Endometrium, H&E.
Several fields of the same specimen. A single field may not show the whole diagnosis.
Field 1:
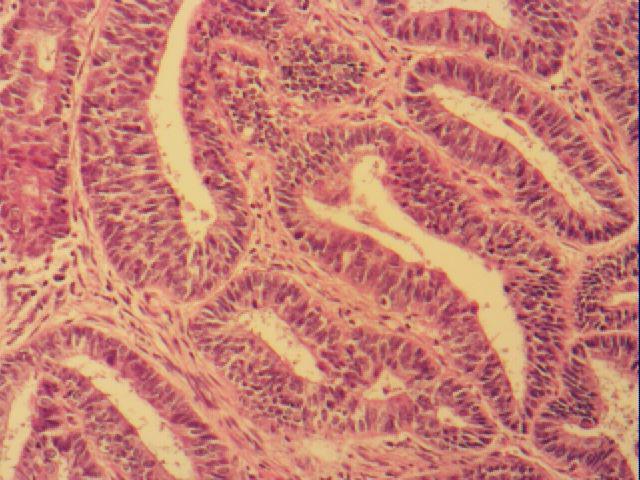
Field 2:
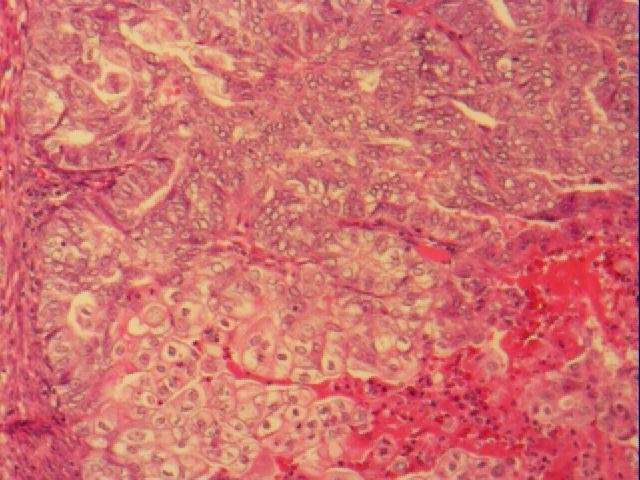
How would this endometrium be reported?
Adenocarcinoma of the endometrium.